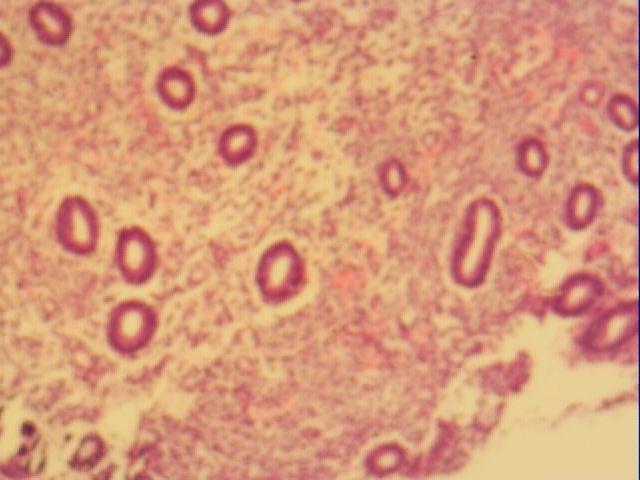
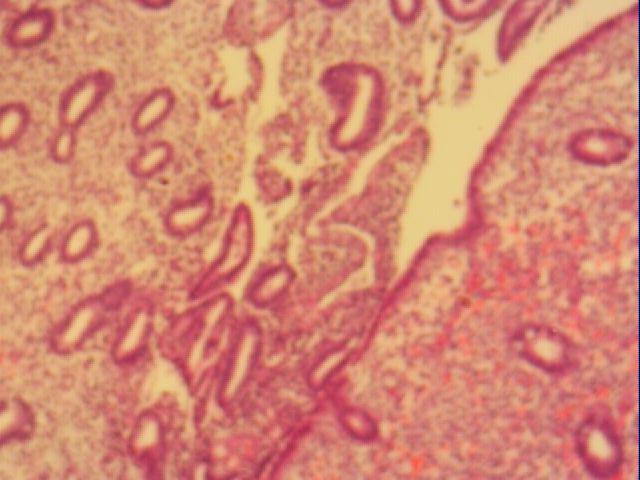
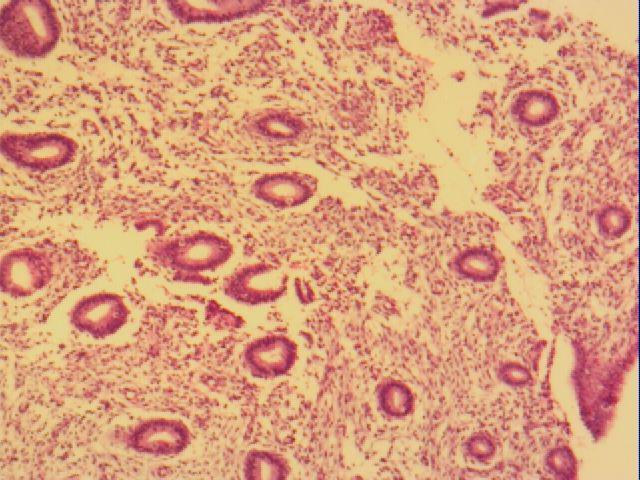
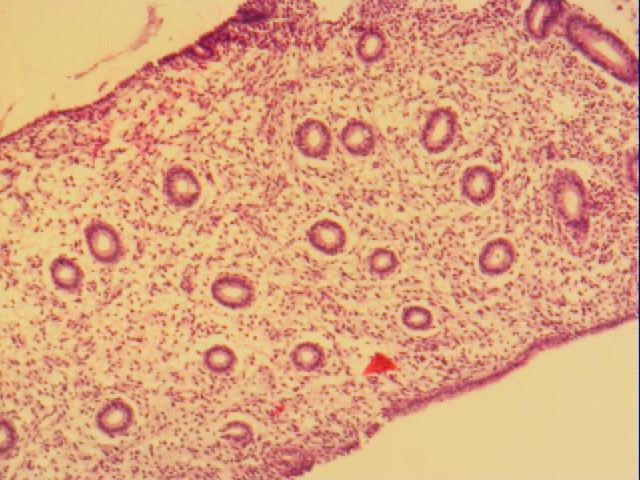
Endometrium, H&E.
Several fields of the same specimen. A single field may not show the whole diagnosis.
Impression: normal proliferative endometrium.